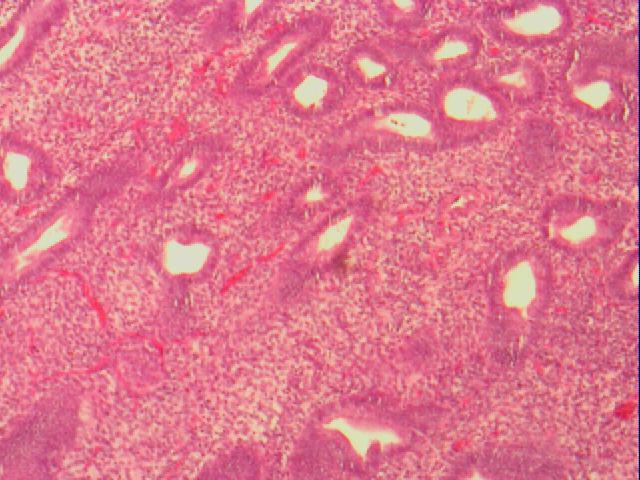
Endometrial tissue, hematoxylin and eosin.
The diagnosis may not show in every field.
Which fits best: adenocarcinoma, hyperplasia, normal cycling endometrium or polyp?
Polyp.